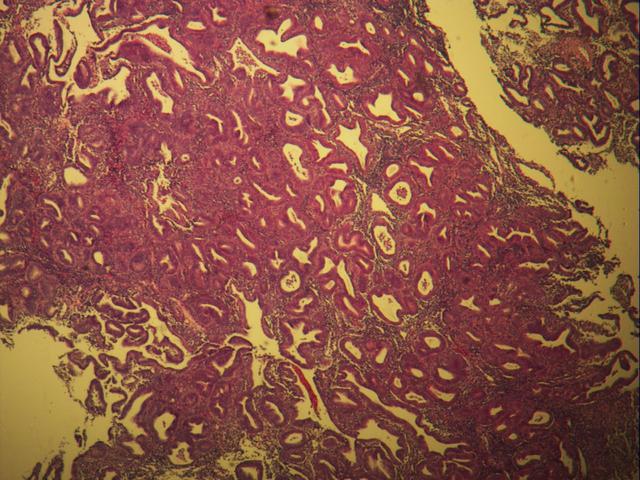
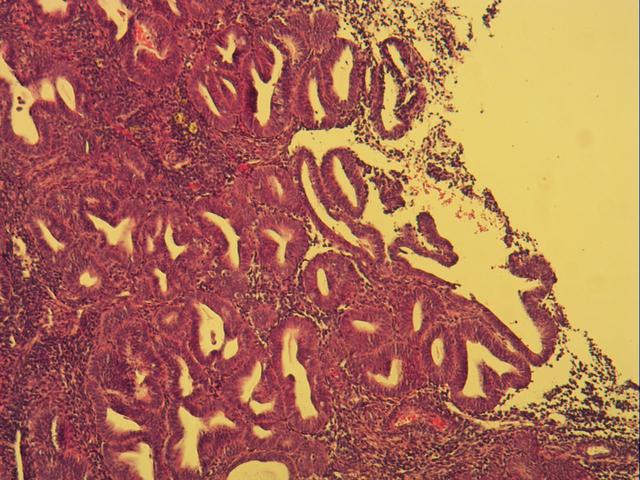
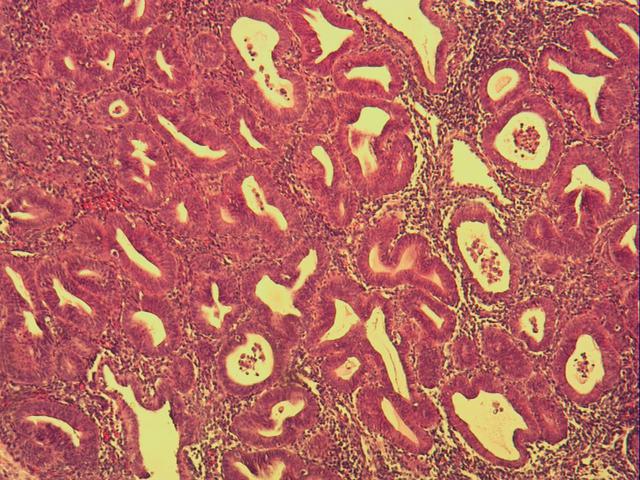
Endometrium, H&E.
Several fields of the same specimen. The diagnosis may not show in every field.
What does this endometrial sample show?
Complex endometrial hyperplasia.